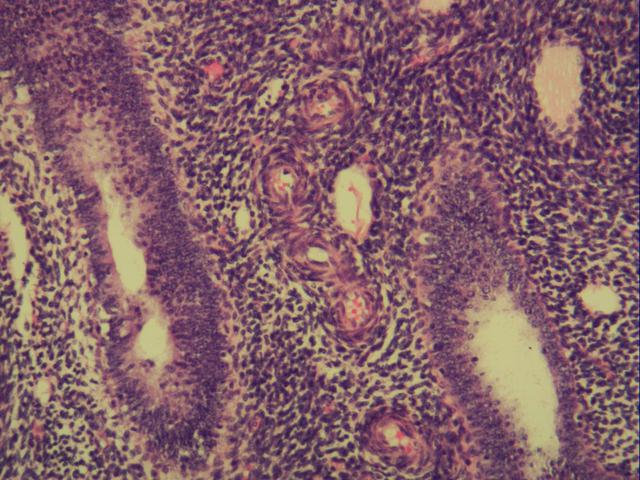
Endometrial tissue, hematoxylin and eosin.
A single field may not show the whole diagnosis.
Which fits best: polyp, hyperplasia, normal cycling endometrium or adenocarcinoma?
Polyp.